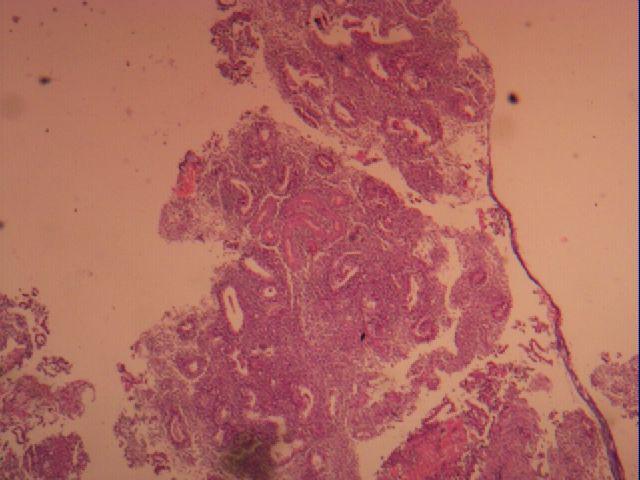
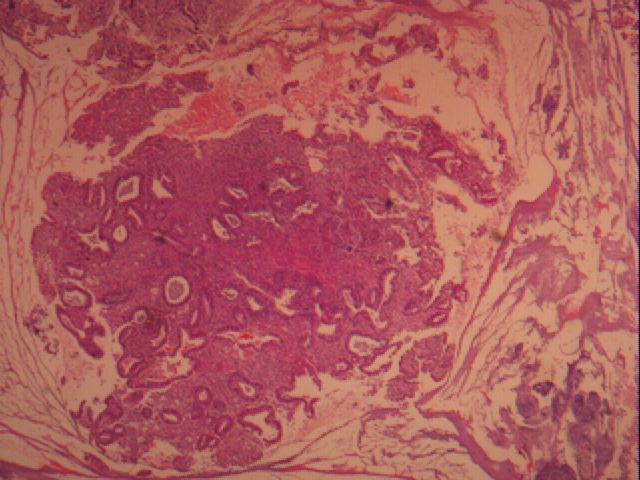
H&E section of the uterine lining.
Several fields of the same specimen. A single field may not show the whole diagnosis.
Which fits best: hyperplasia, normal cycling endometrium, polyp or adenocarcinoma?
Hyperplasia.
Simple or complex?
Complex.